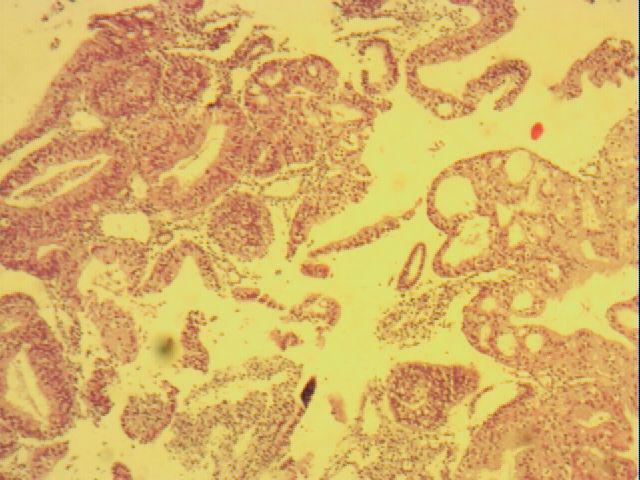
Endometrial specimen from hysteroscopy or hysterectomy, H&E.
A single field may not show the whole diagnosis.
Impression: complex endometrial hyperplasia.